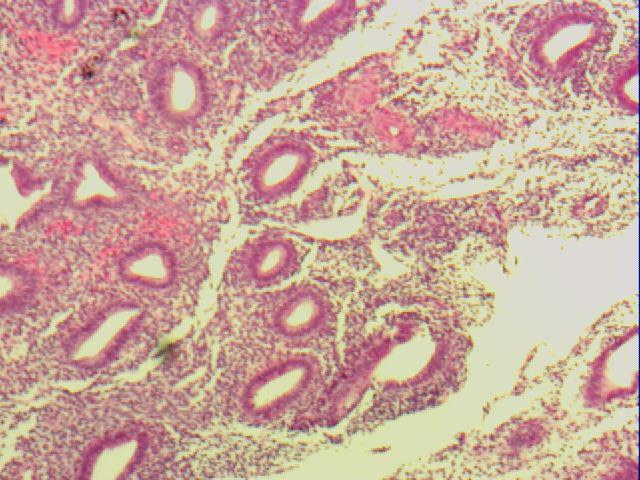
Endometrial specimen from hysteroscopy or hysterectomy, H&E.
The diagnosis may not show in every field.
Appearances are of normal endometrium, proliferative (follicular) phase.